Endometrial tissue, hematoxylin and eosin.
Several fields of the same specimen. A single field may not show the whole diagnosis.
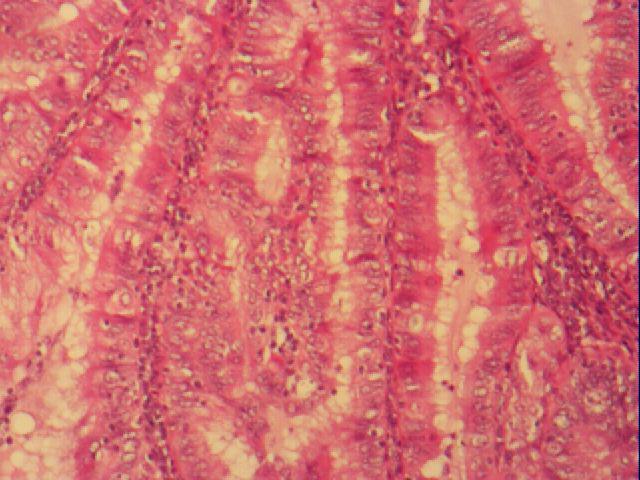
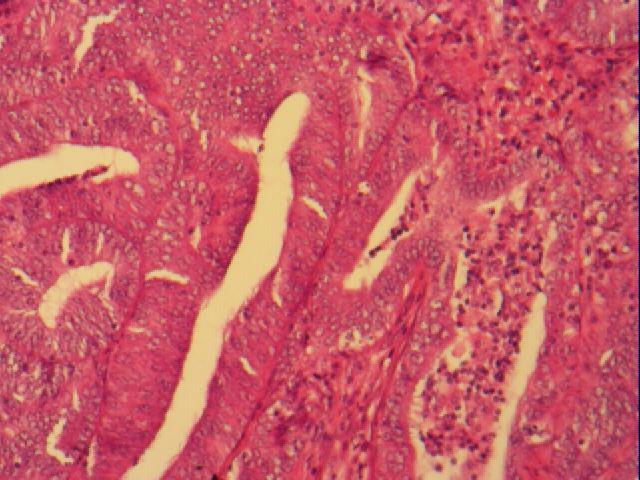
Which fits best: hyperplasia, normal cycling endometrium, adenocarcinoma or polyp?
Adenocarcinoma.